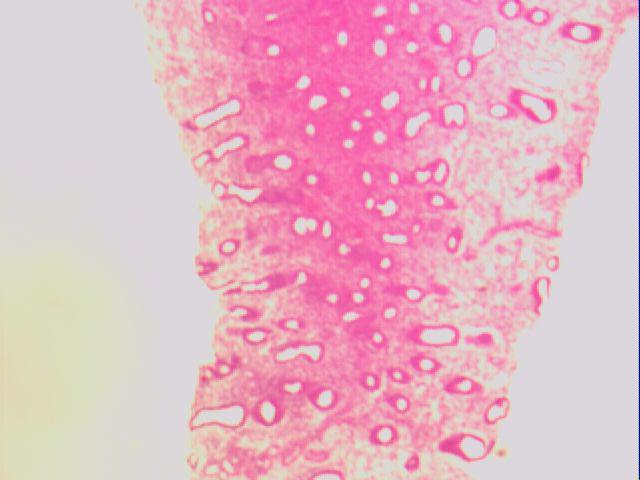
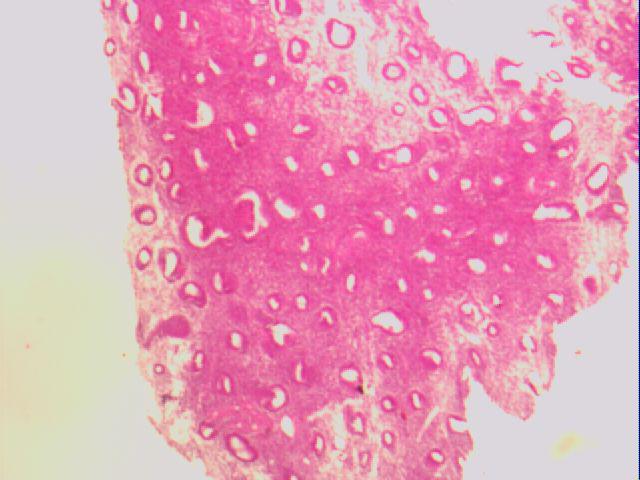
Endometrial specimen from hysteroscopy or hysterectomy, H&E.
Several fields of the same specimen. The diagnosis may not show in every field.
Appearances are of a benign endometrial polyp.